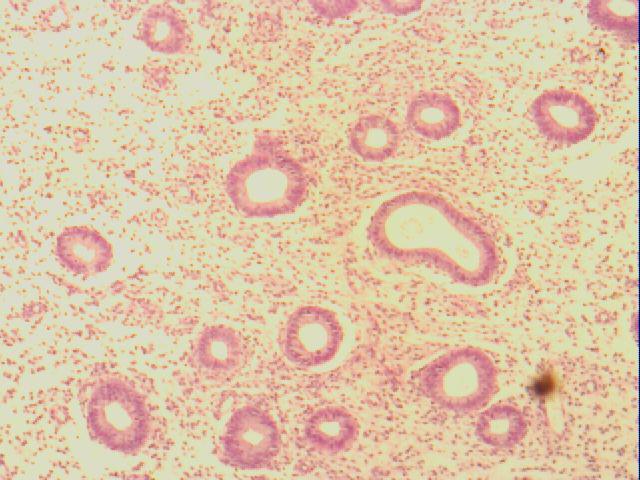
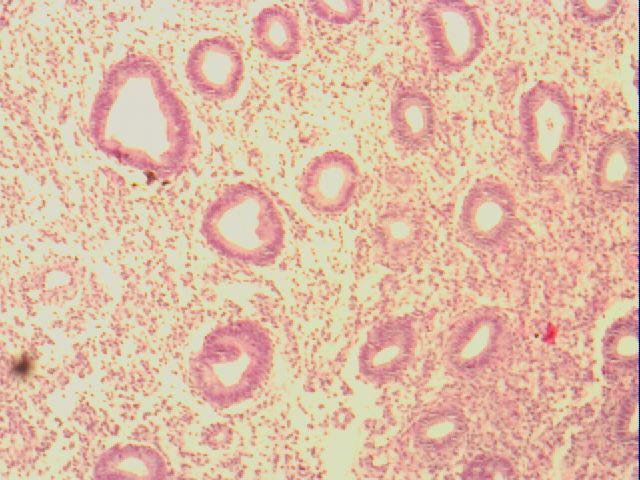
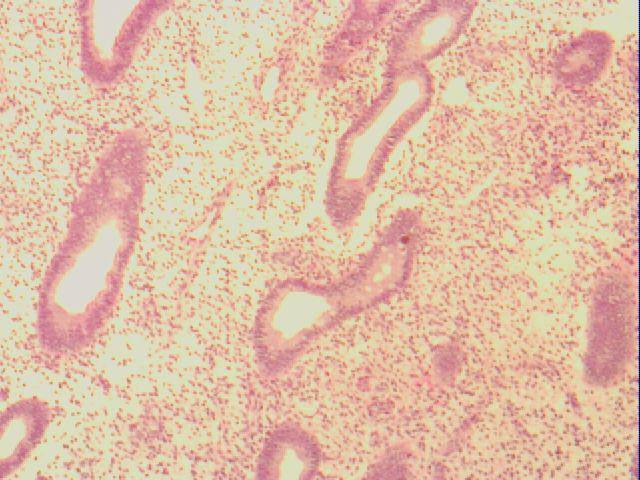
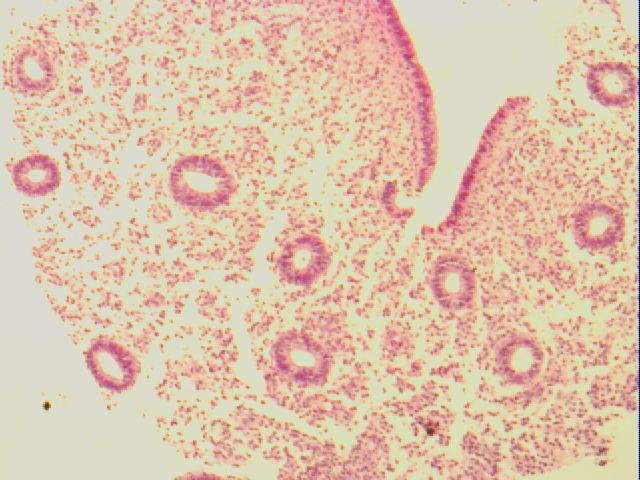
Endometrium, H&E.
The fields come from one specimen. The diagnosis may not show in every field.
Diagnosis: normal proliferative endometrium.